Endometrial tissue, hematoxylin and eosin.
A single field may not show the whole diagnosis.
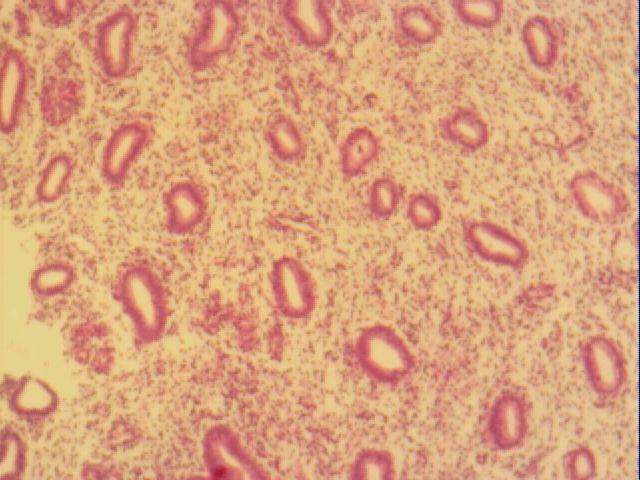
Impression: normal proliferative endometrium.